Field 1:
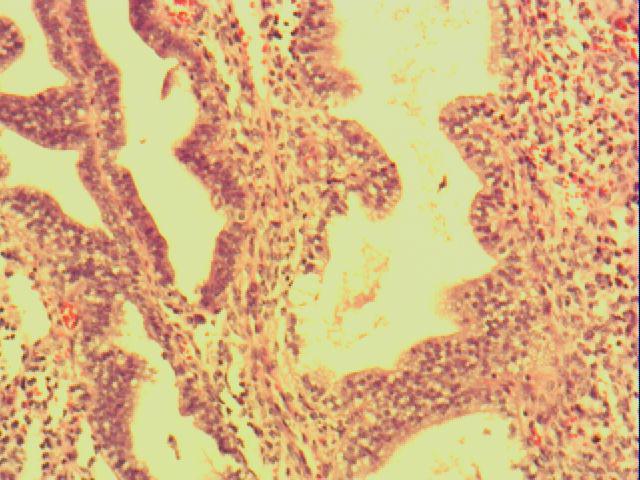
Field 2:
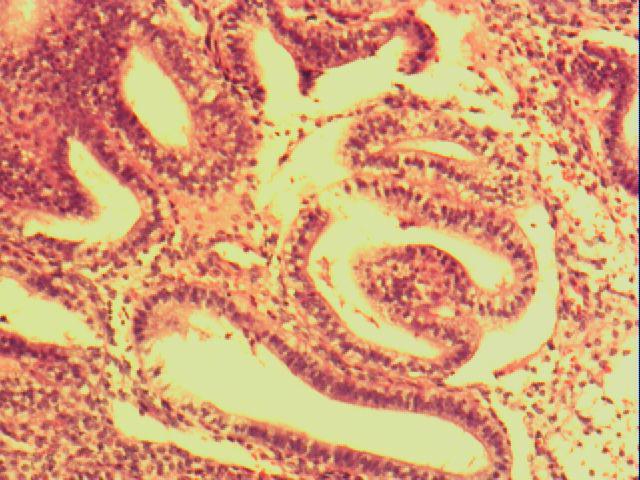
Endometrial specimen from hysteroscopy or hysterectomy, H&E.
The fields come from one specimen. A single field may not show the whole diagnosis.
Impression: normal endometrium, secretory (luteal) phase.